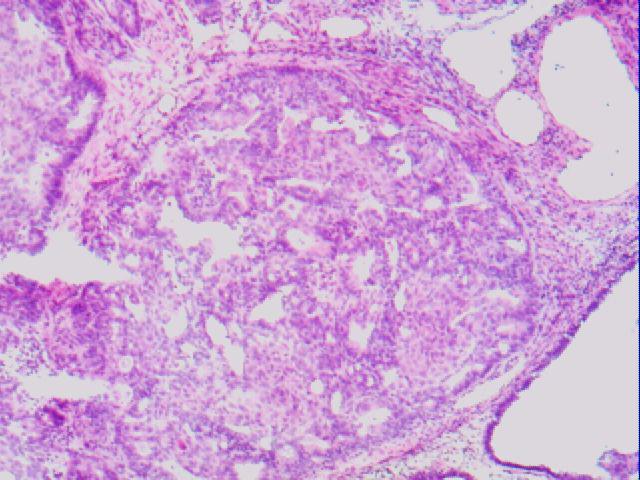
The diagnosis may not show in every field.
Endometrium, H&E.
The findings are those of adenocarcinoma of the endometrium.